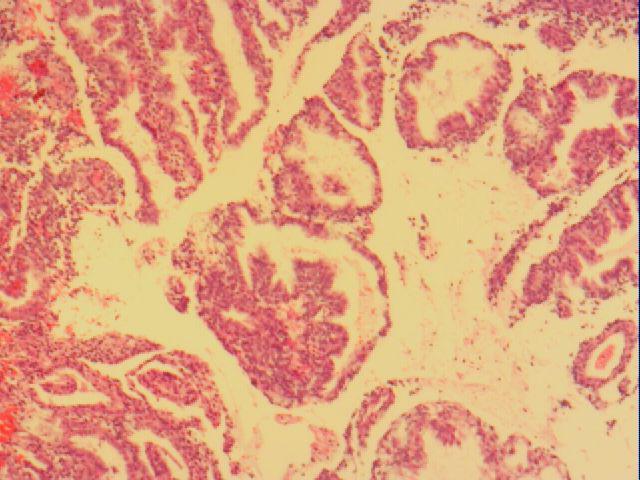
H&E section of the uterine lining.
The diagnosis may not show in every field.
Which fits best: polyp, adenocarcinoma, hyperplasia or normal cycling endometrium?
Normal cycling endometrium.
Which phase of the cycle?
Secretory.